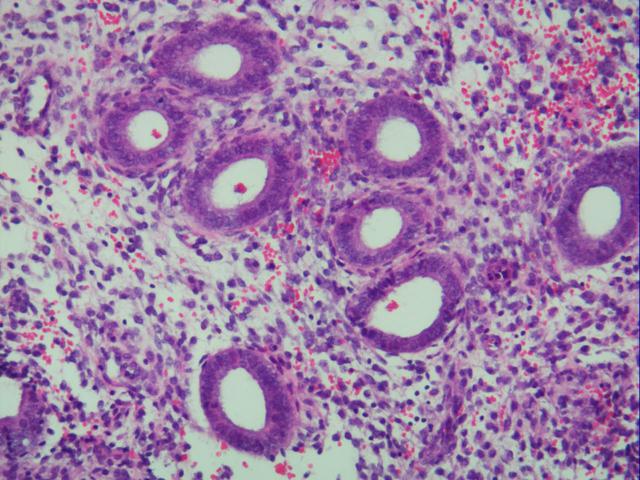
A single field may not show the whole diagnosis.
Endometrial specimen from hysteroscopy or hysterectomy, H&E.
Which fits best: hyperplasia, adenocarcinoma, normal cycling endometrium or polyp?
Normal cycling endometrium.
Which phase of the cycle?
Proliferative.